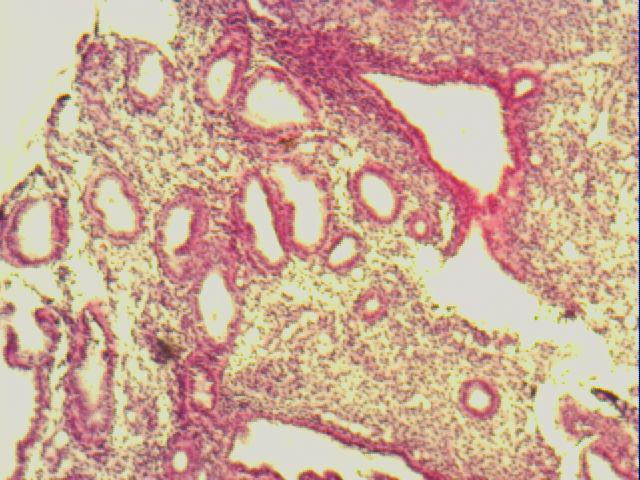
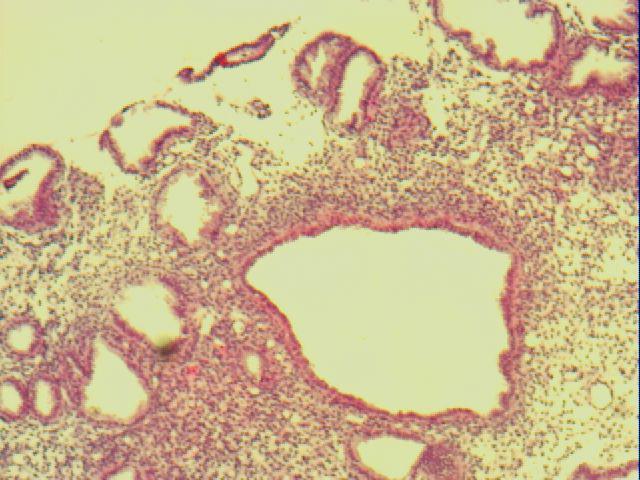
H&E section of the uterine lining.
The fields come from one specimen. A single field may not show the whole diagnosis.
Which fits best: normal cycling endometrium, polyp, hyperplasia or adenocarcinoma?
Normal cycling endometrium.
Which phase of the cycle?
Secretory.